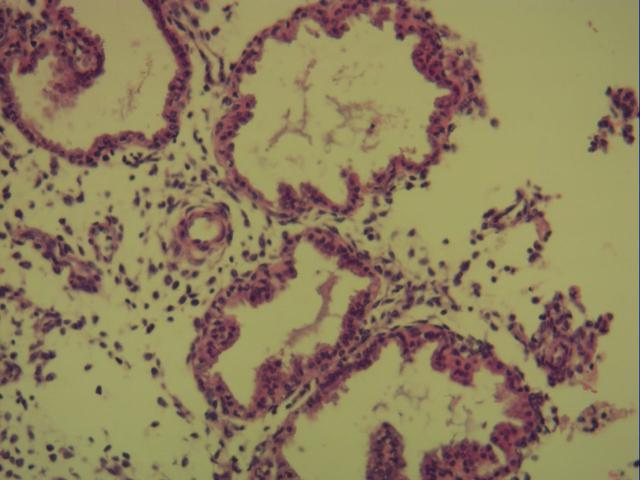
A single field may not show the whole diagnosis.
Endometrial specimen from hysteroscopy or hysterectomy, H&E.
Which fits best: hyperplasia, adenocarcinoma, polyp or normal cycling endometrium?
Normal cycling endometrium.
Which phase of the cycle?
Secretory.